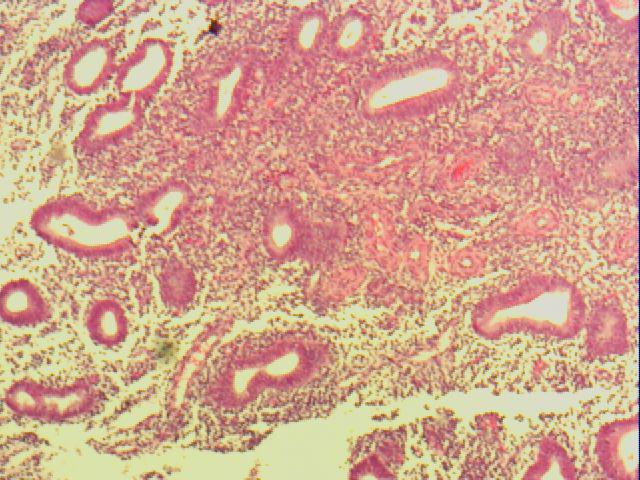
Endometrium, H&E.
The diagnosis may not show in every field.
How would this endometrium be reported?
Normal proliferative endometrium.